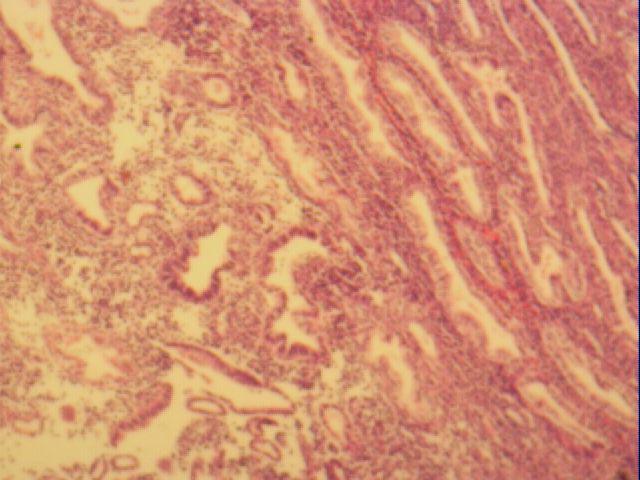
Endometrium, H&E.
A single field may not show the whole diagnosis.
Impression: normal endometrium, secretory (luteal) phase.